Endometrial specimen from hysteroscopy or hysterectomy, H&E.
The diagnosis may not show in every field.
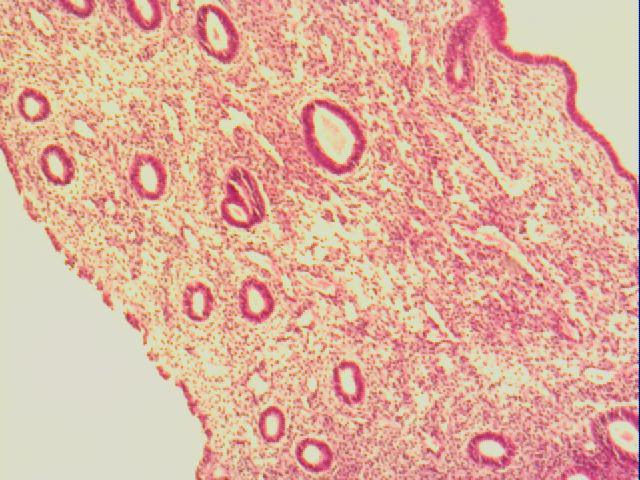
The tissue shows normal proliferative endometrium.